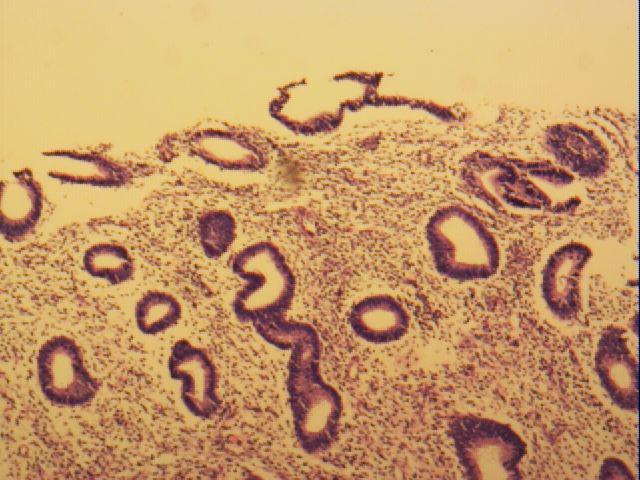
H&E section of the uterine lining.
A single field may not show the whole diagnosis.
Diagnosis: proliferative-phase endometrium.